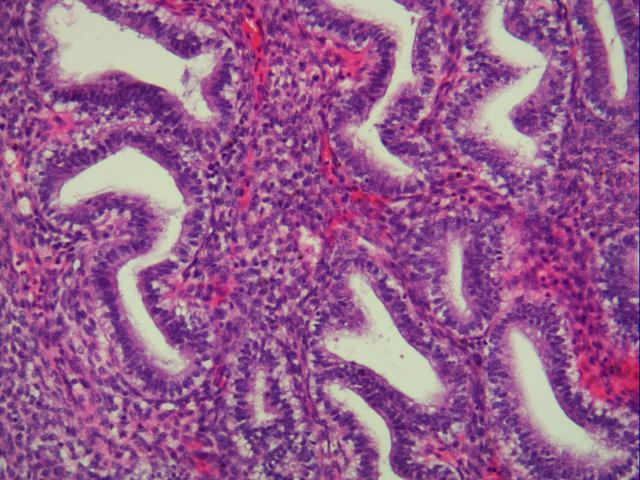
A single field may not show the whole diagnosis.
Endometrium, H&E.
Diagnosis: normal secretory endometrium.